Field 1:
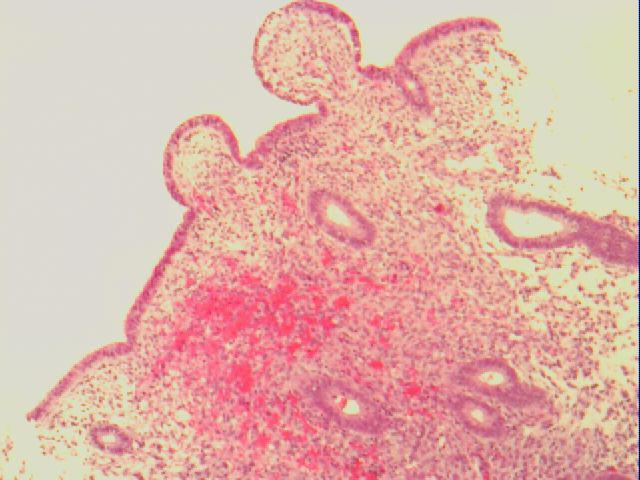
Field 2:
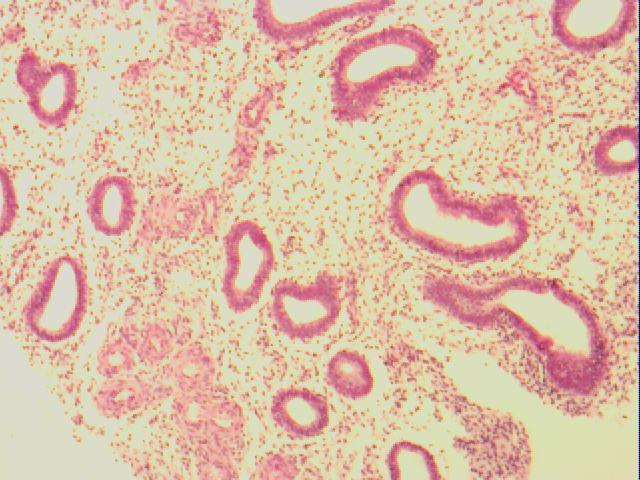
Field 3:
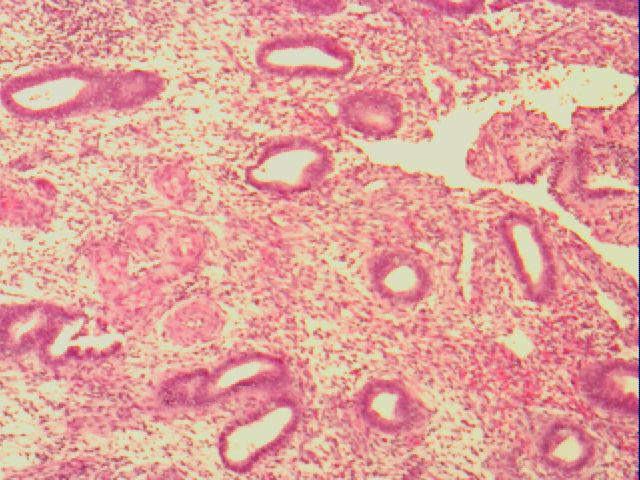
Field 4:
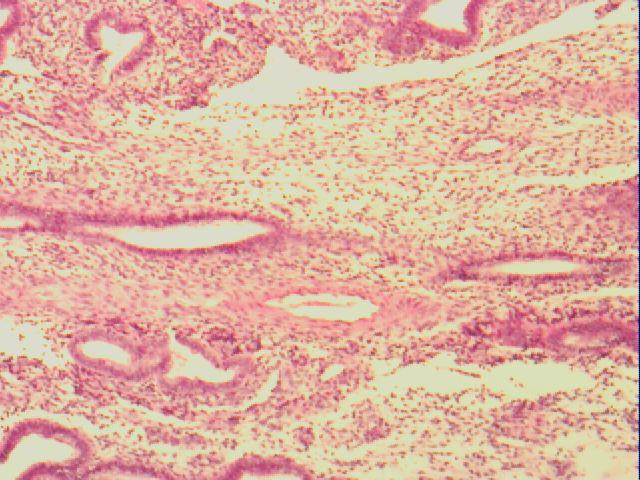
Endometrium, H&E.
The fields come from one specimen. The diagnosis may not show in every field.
Diagnosis: benign endometrial polyp.